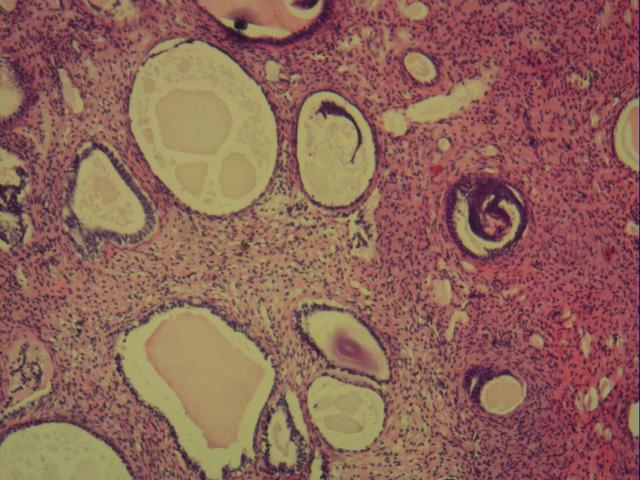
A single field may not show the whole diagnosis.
Endometrium, H&E.
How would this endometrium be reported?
Endometrial polyp.